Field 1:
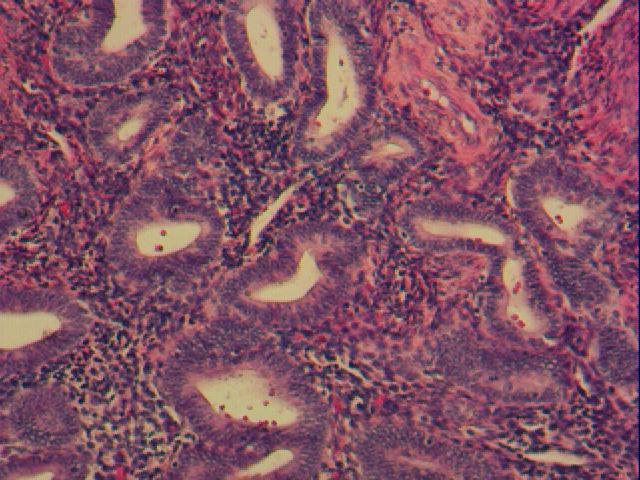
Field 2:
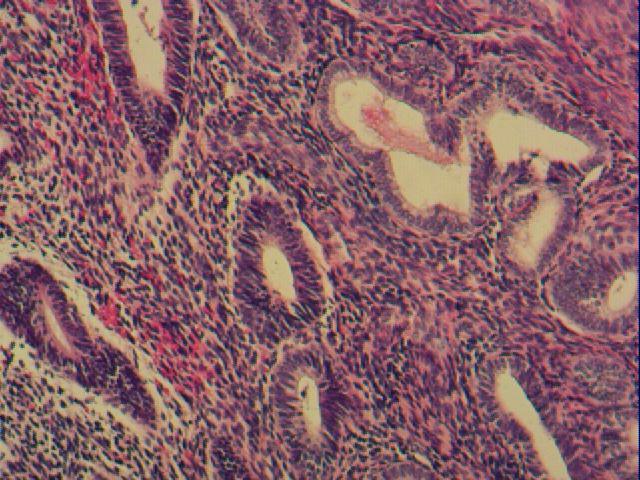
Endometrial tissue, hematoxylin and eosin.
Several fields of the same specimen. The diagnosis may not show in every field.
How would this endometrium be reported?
Normal endometrium, proliferative (follicular) phase.